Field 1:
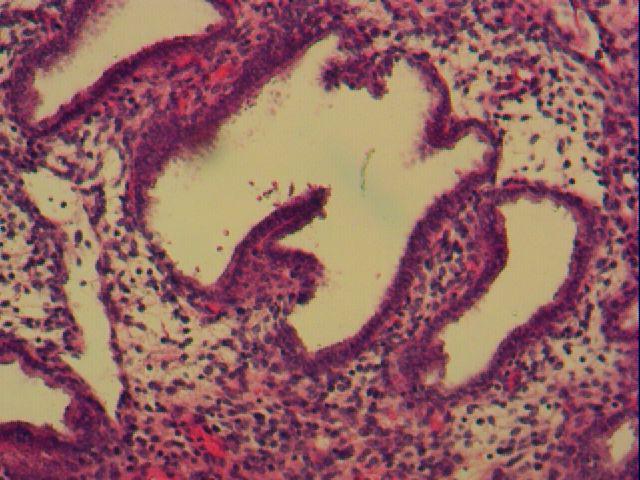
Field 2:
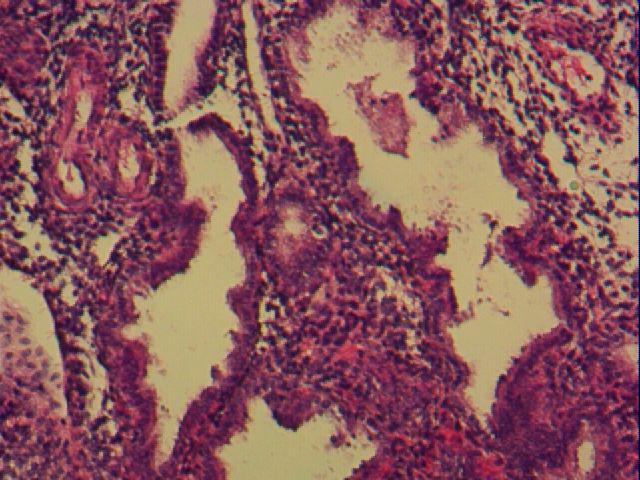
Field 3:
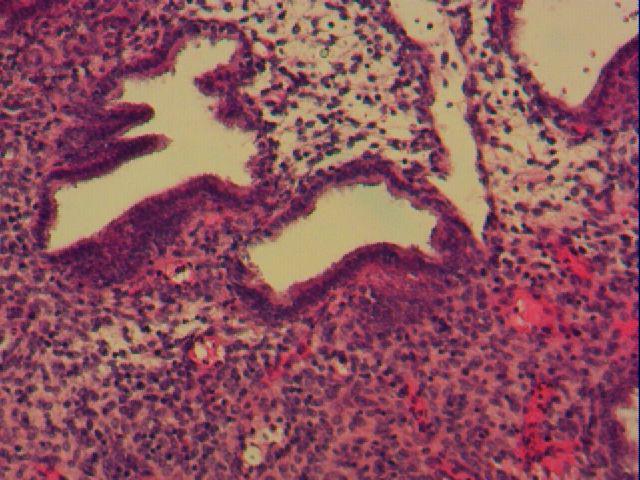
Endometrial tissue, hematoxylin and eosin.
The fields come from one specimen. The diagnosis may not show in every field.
Diagnosis: normal endometrium, secretory (luteal) phase.